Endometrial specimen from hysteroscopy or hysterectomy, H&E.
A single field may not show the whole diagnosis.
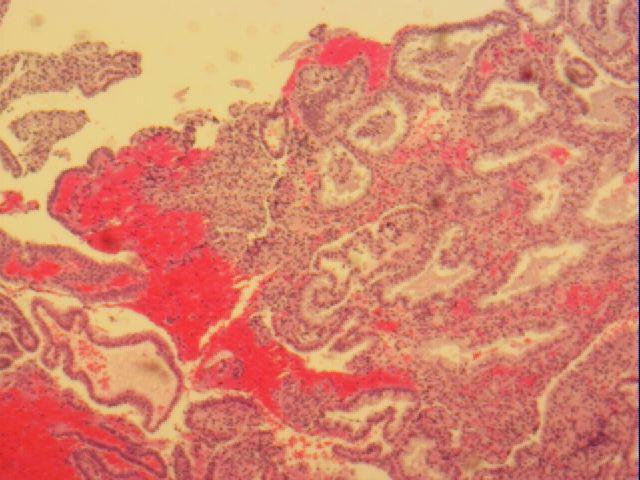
The tissue shows normal endometrium, secretory (luteal) phase.